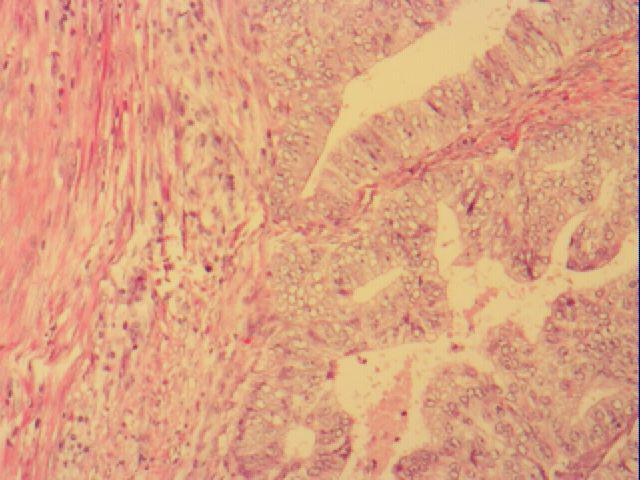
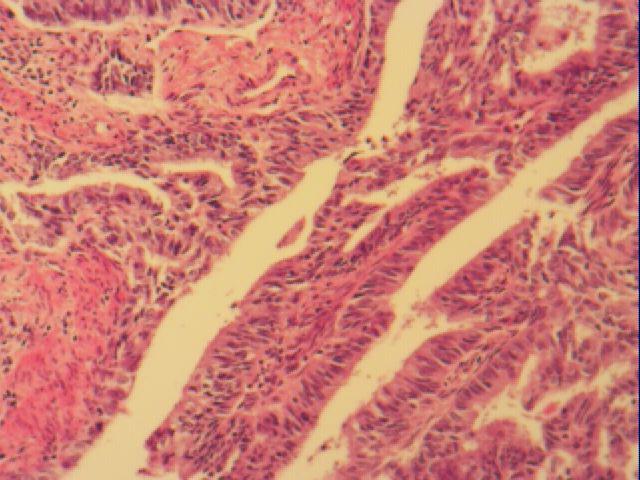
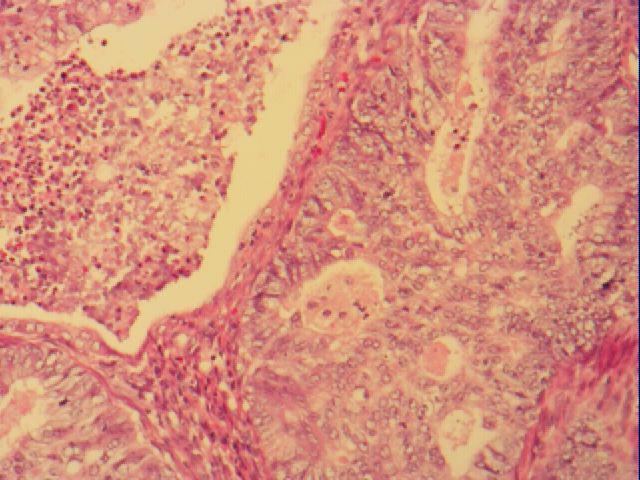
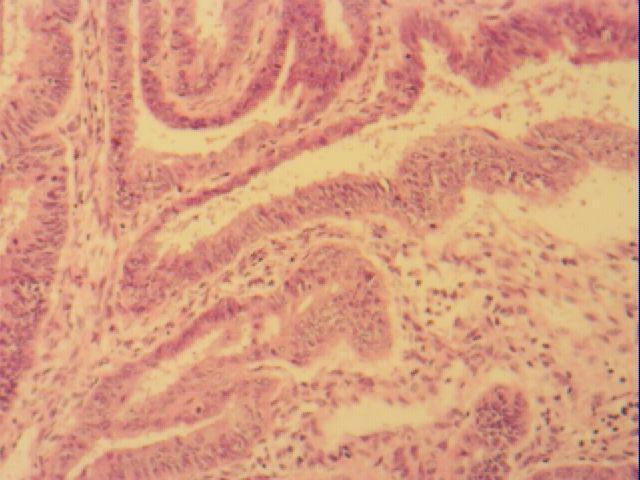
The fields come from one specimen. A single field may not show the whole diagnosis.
Endometrium, H&E.
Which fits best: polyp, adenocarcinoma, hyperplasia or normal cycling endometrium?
Adenocarcinoma.